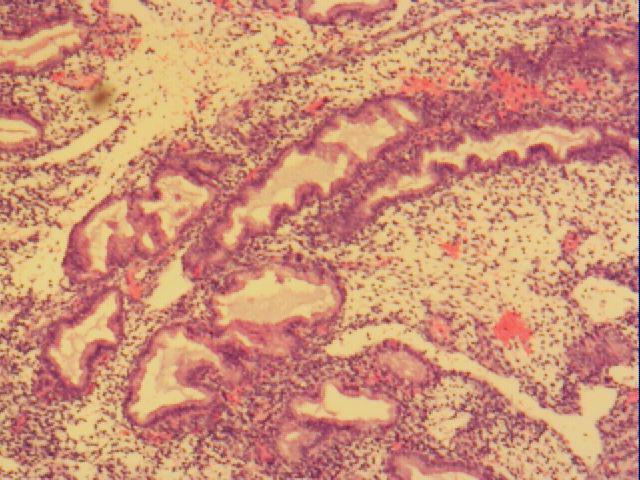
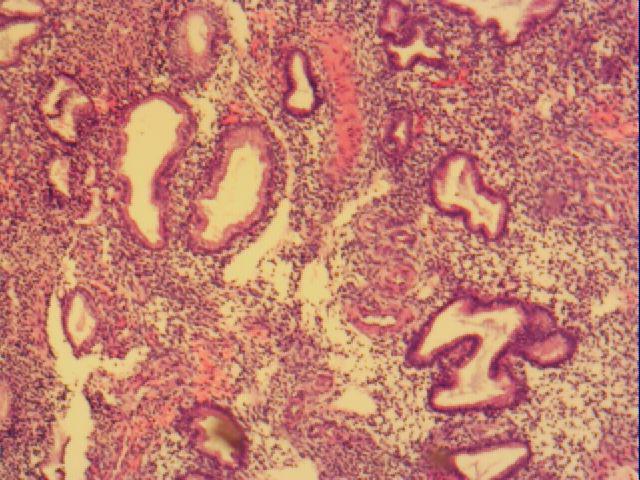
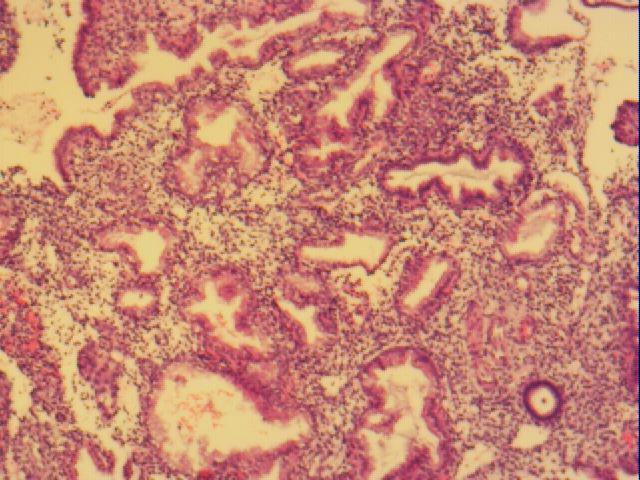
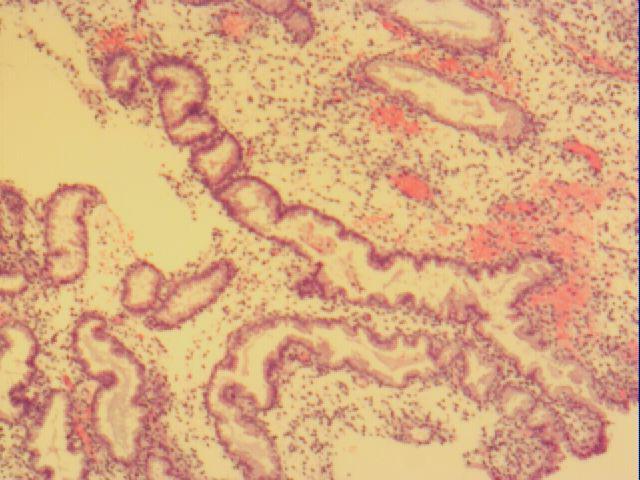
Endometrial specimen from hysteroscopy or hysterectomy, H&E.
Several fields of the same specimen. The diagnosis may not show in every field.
Impression: normal secretory endometrium.